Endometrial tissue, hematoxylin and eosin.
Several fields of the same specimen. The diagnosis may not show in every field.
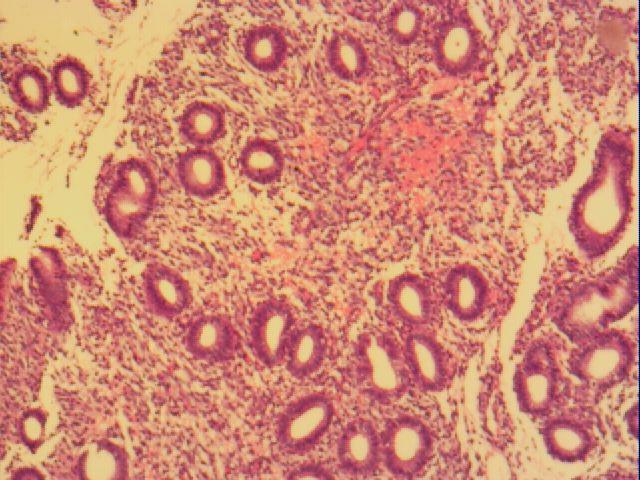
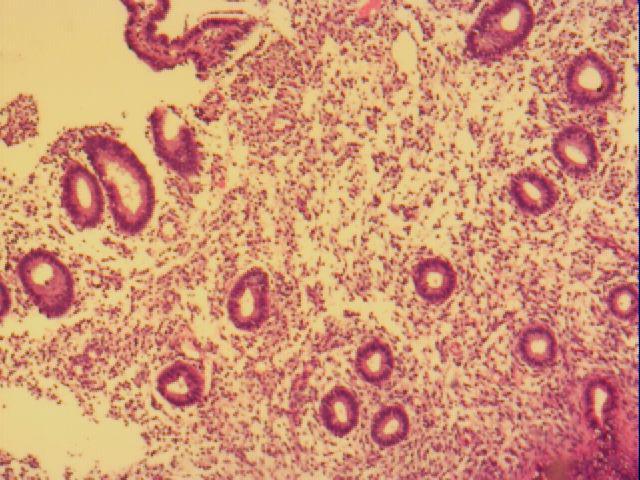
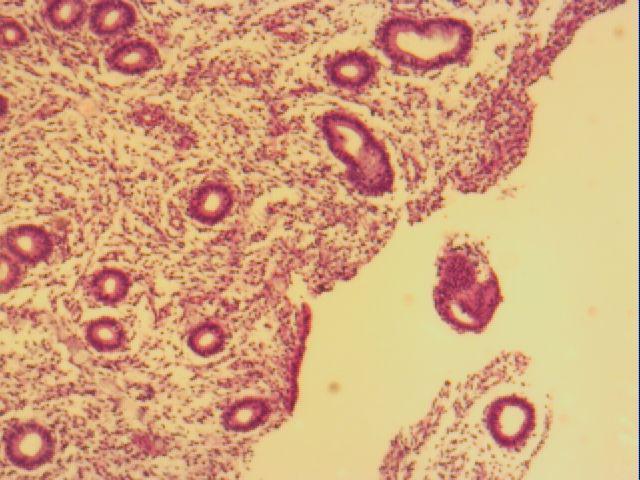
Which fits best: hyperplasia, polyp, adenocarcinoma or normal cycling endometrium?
Normal cycling endometrium.
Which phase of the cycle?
Proliferative.